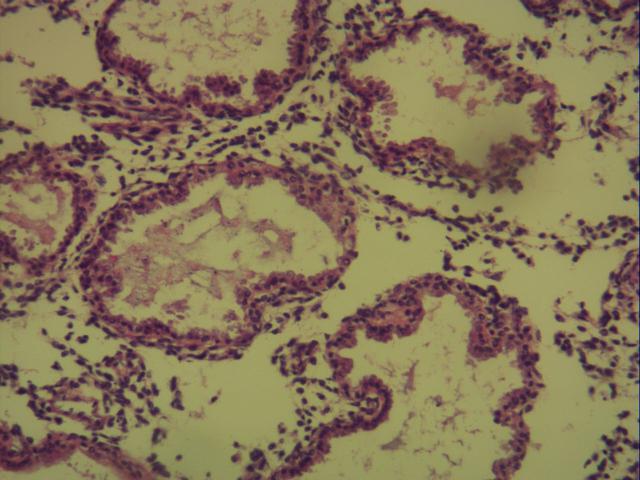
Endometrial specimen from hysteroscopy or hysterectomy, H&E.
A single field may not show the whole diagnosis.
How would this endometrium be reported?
Normal secretory endometrium.